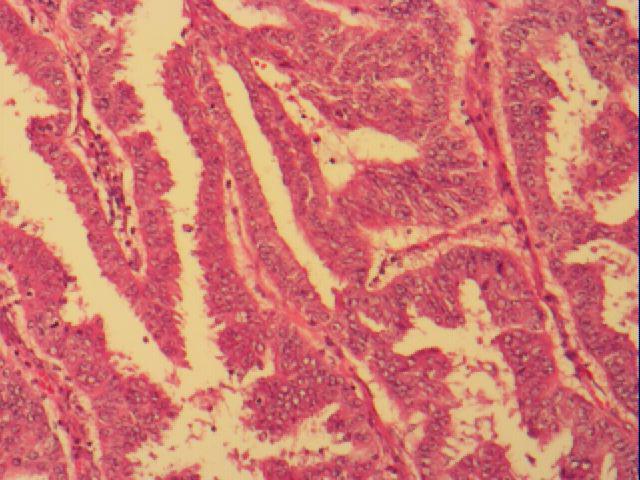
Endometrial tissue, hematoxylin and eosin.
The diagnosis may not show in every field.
The findings are those of endometrial adenocarcinoma.